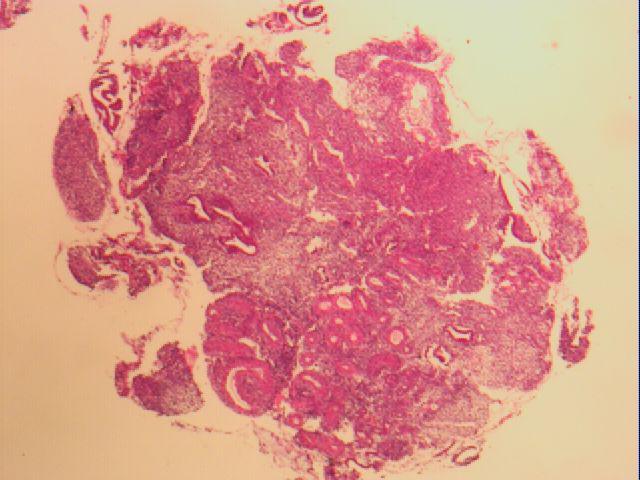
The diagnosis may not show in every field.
Endometrial tissue, hematoxylin and eosin.
The findings are those of an endometrial polyp.